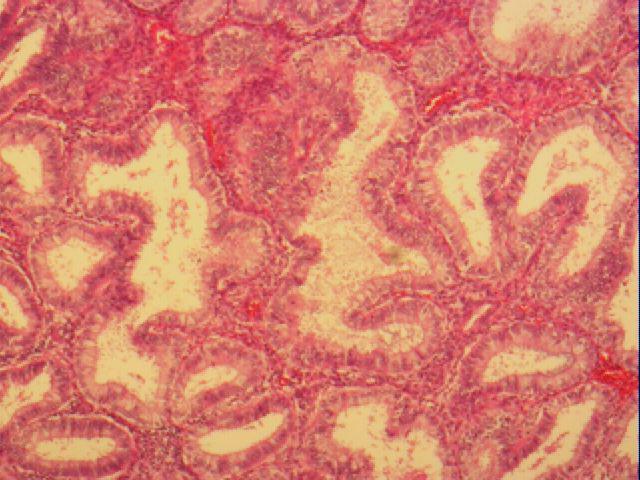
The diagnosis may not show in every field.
Endometrial specimen from hysteroscopy or hysterectomy, H&E.
Diagnosis: normal secretory endometrium.